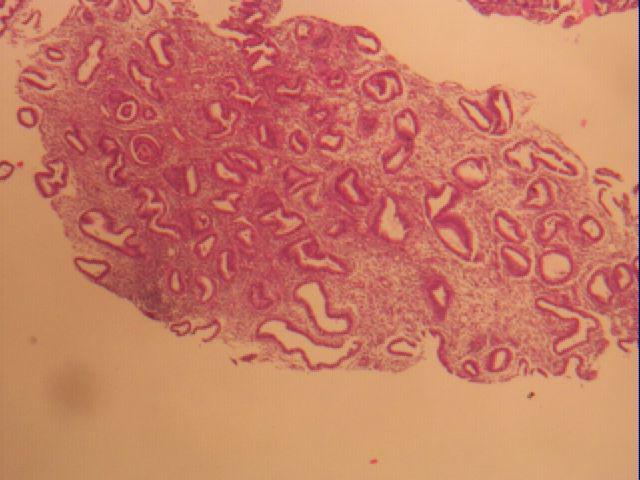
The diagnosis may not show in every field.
Endometrial specimen from hysteroscopy or hysterectomy, H&E.
The findings are those of a benign endometrial polyp.